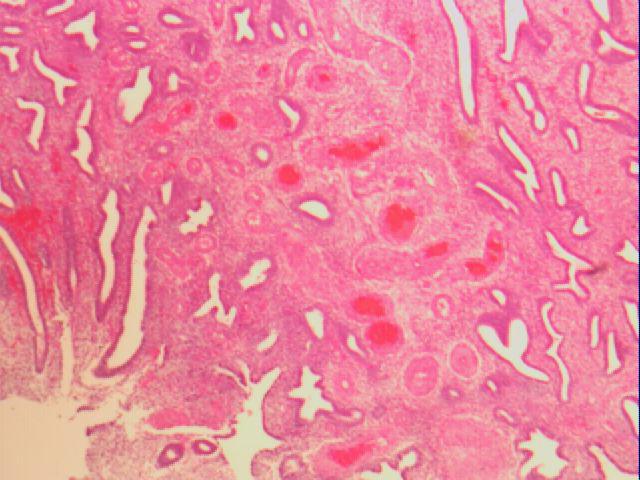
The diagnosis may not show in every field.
Endometrium, H&E.
The findings are those of an endometrial polyp.